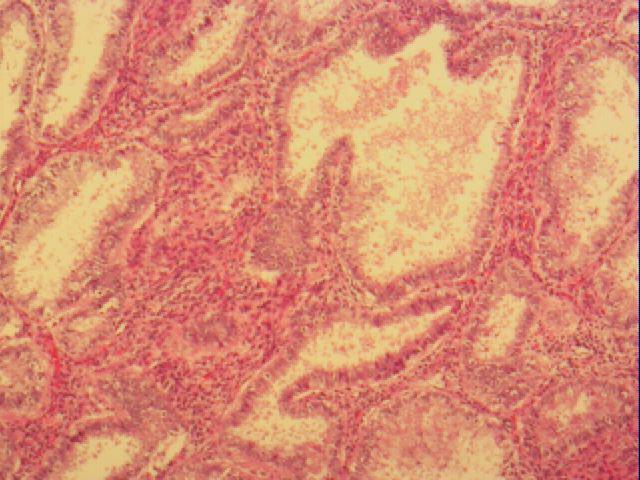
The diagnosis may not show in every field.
Endometrial tissue, hematoxylin and eosin.
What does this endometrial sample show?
Normal secretory endometrium.